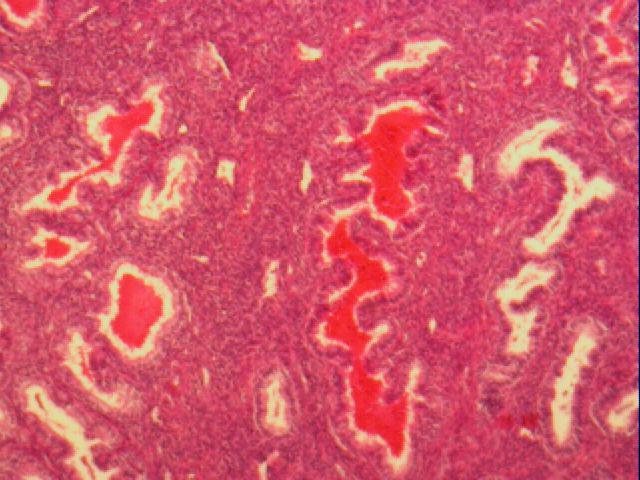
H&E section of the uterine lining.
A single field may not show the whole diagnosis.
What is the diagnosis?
Normal secretory endometrium.